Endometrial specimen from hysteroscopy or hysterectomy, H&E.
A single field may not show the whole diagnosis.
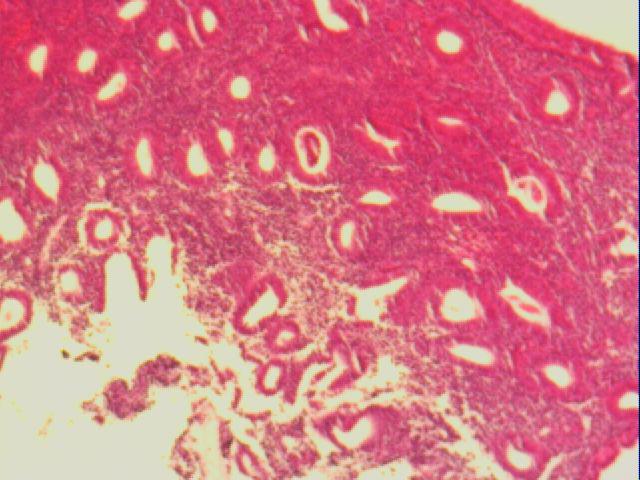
Diagnosis: proliferative-phase endometrium.